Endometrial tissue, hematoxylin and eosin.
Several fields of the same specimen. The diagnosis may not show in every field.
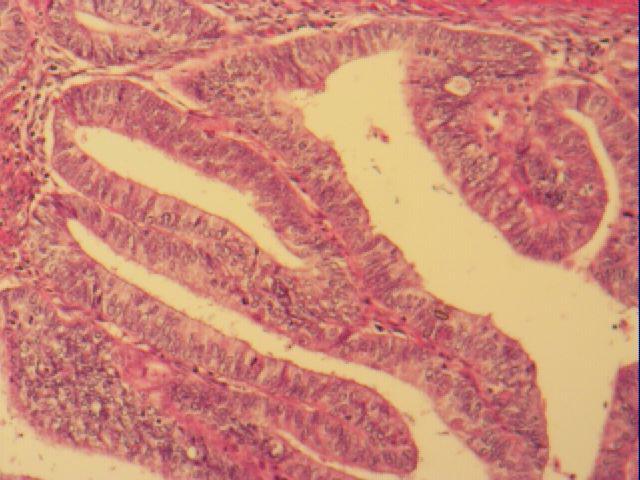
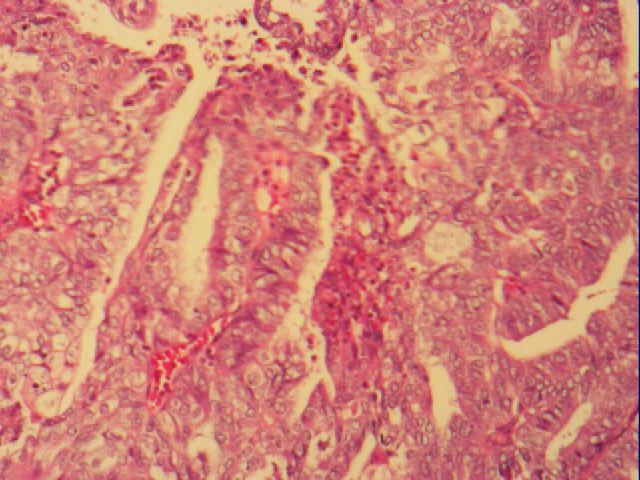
Impression: endometrial adenocarcinoma.